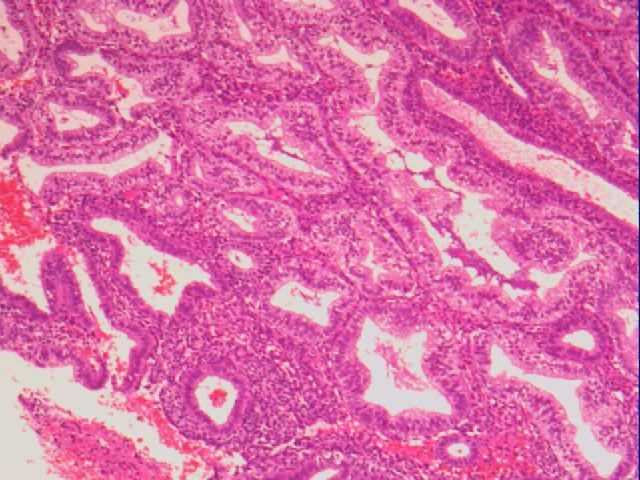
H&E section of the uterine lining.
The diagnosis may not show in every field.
The tissue shows endometrial hyperplasia, complex pattern.